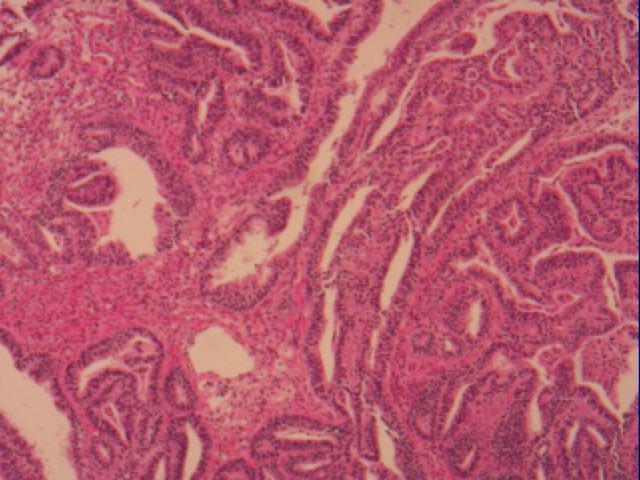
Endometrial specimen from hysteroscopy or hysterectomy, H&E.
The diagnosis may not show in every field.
The tissue shows endometrial adenocarcinoma.